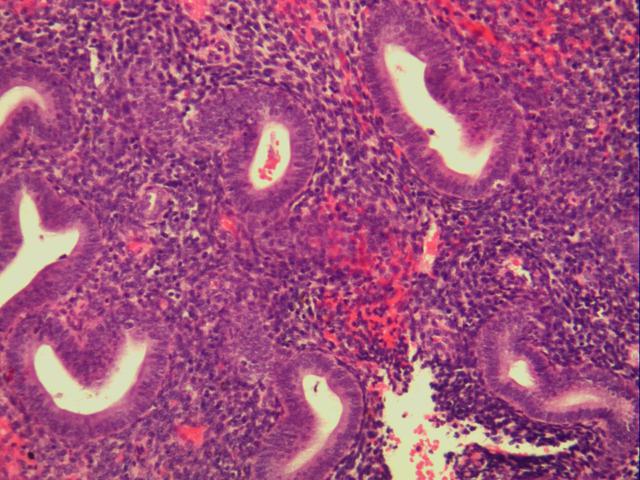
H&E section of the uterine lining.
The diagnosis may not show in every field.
Impression: endometrial polyp.